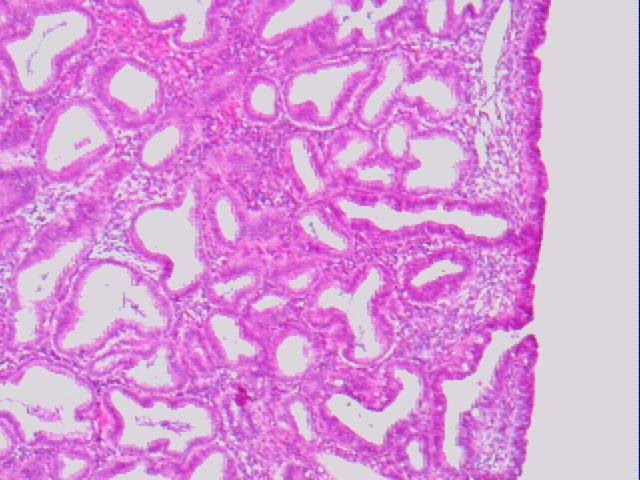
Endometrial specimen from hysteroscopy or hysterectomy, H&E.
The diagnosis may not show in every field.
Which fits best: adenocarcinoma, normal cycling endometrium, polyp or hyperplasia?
Normal cycling endometrium.
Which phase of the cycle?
Secretory.